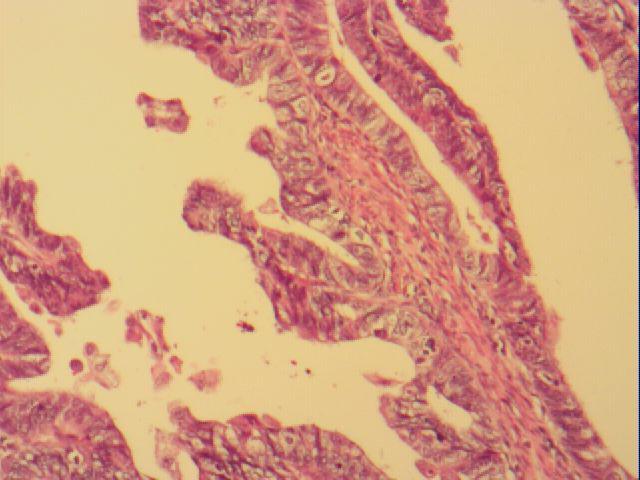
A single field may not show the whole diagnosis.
H&E section of the uterine lining.
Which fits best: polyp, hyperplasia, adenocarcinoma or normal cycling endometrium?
Adenocarcinoma.